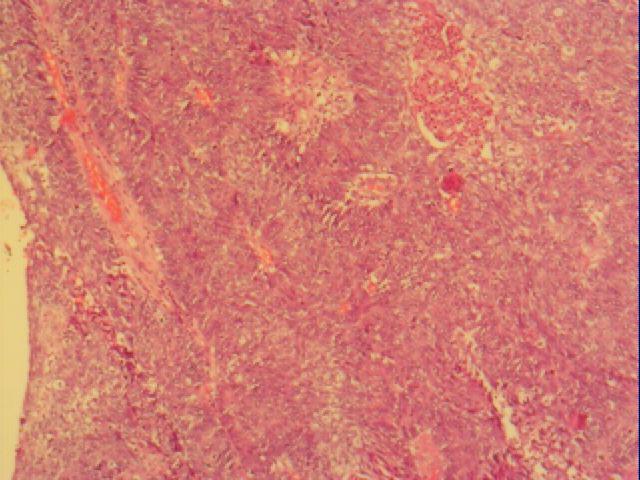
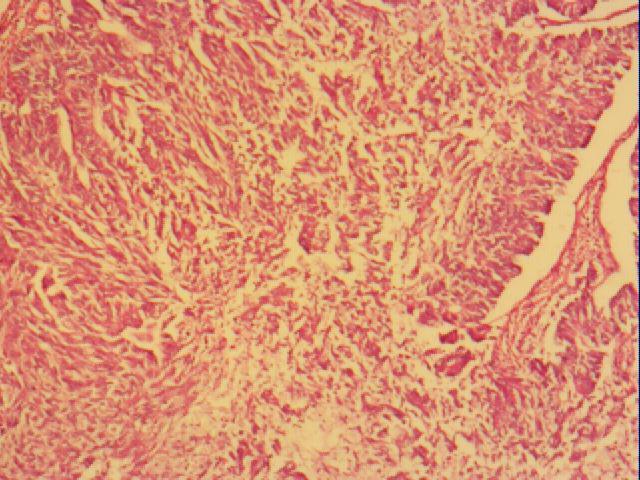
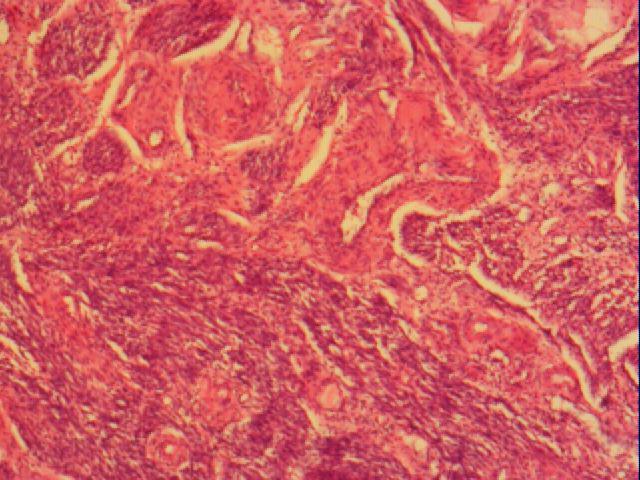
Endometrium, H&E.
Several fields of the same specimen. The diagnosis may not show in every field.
Impression: endometrial adenocarcinoma.